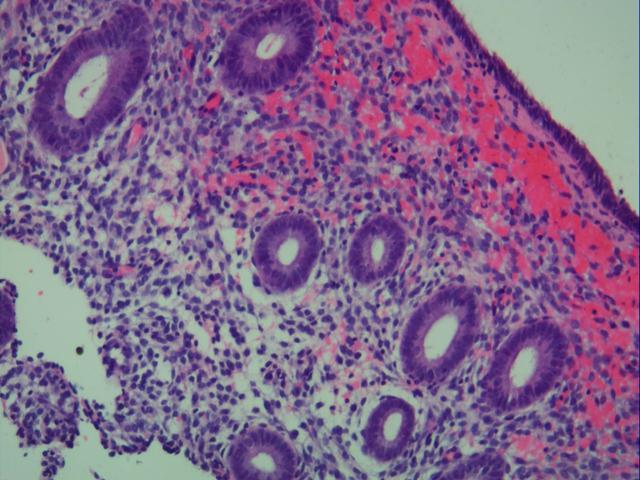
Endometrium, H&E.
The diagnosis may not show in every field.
Diagnosis: normal proliferative endometrium.